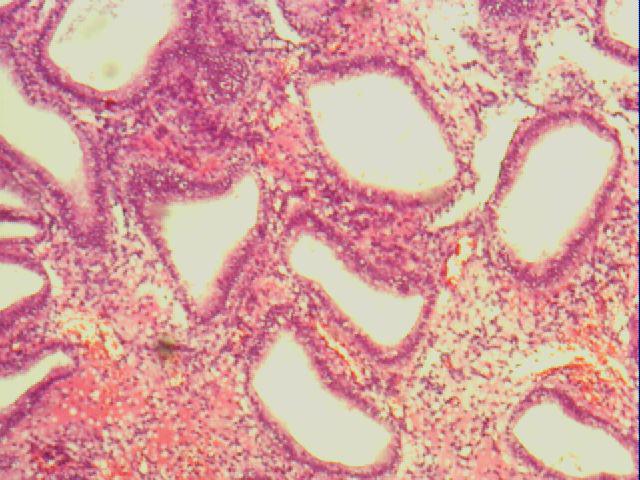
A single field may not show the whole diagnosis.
Endometrial tissue, hematoxylin and eosin.
Impression: secretory-phase endometrium.